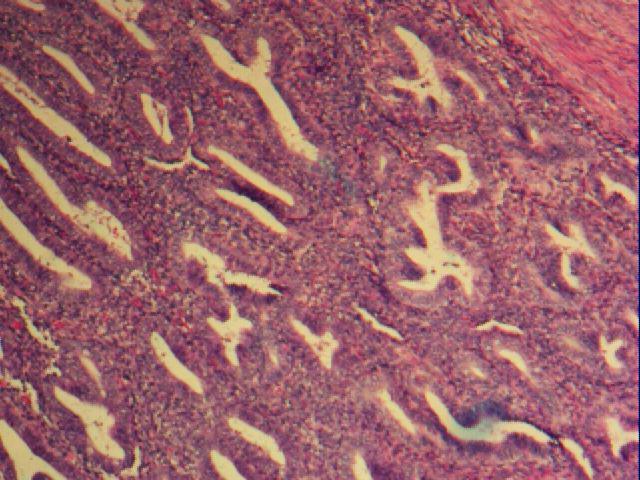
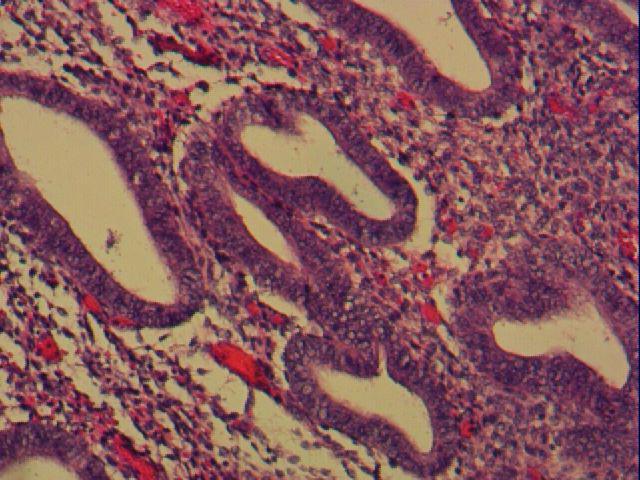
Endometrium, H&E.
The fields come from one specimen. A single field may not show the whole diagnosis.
Diagnosis: normal endometrium, proliferative (follicular) phase.